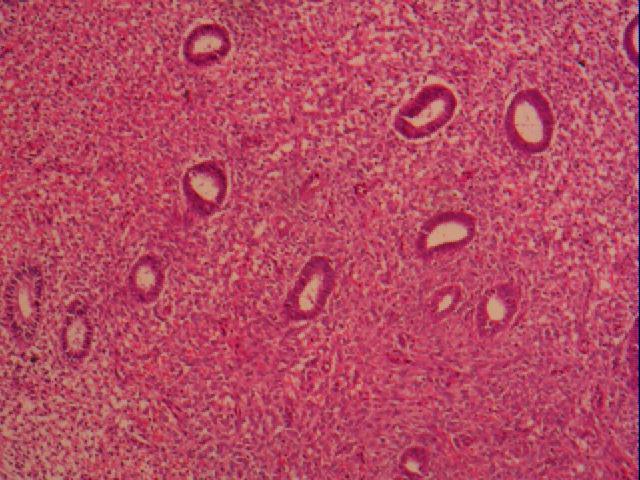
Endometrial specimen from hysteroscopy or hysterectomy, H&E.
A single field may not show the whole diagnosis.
The tissue shows normal endometrium, proliferative (follicular) phase.